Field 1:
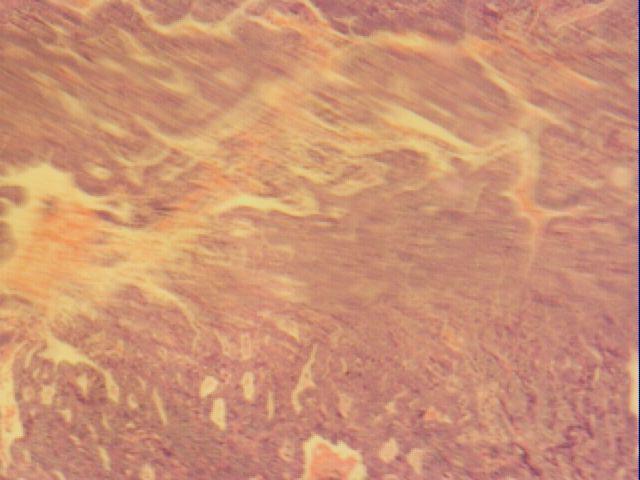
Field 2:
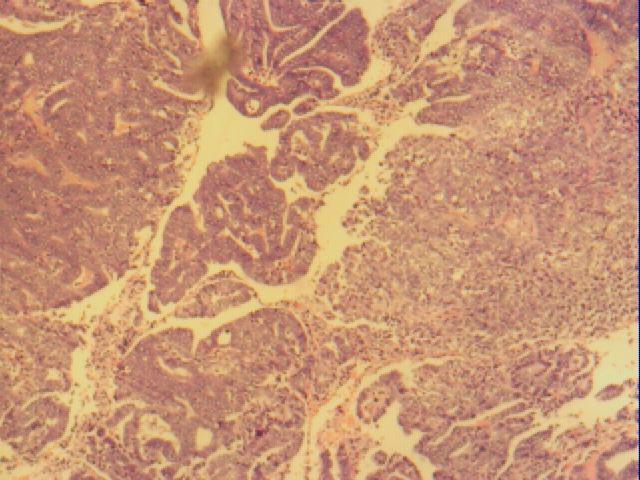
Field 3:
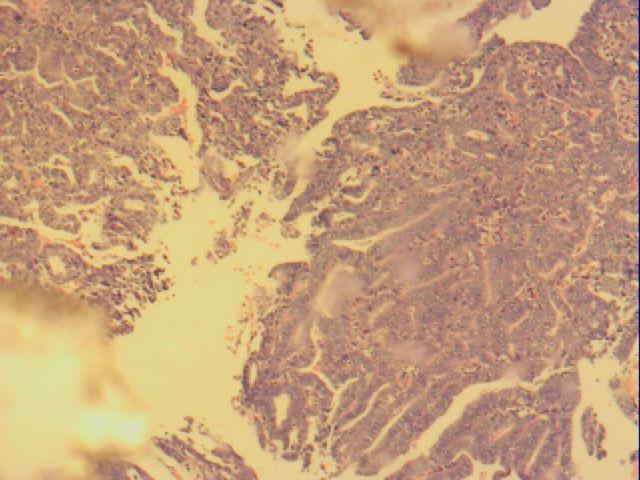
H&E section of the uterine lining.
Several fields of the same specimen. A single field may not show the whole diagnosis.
Diagnosis: endometrial adenocarcinoma.